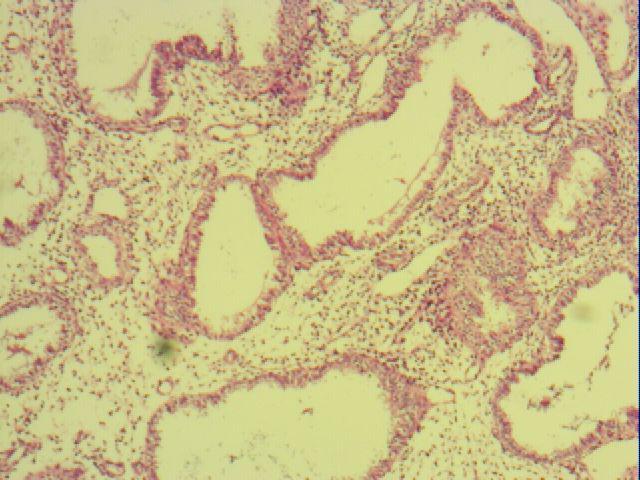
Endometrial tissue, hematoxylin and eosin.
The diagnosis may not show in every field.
Appearances are of secretory-phase endometrium.